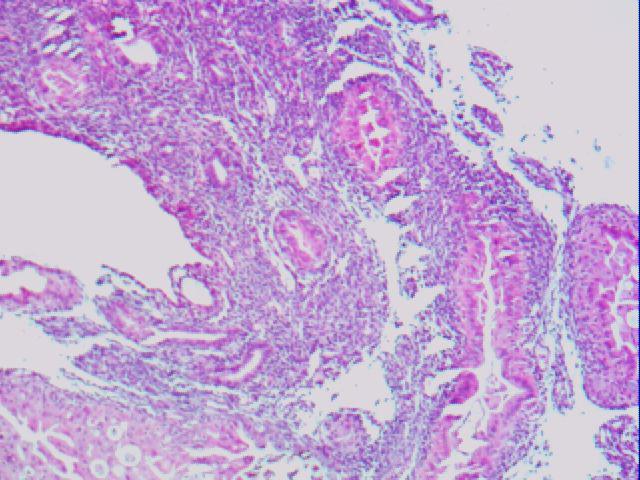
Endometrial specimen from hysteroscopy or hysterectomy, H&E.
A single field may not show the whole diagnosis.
The findings are those of complex endometrial hyperplasia.